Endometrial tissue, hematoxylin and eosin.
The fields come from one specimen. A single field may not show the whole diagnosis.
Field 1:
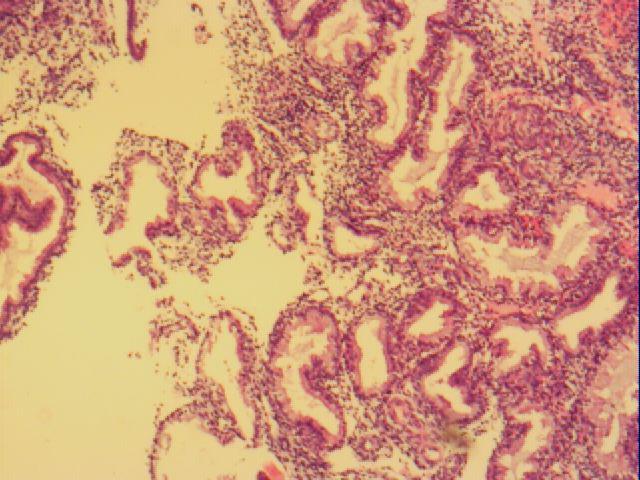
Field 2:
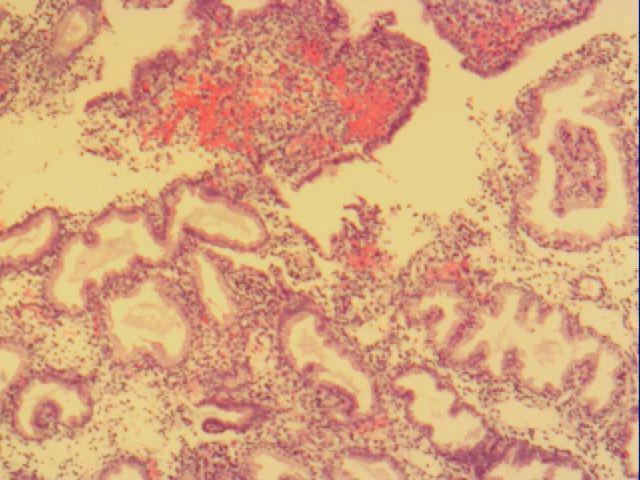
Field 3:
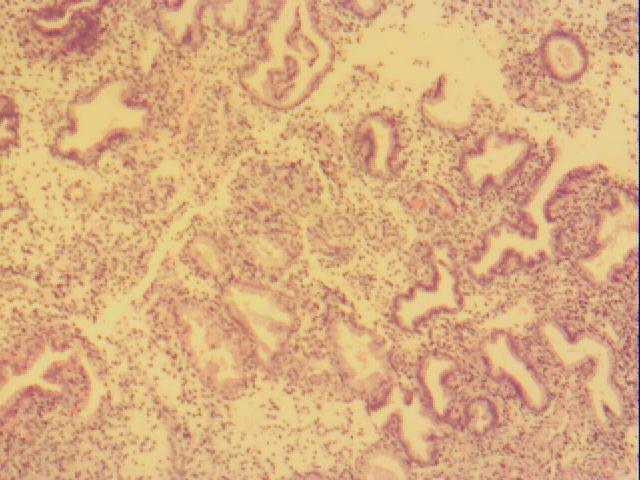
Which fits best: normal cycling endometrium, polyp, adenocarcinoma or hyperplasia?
Normal cycling endometrium.
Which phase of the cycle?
Secretory.